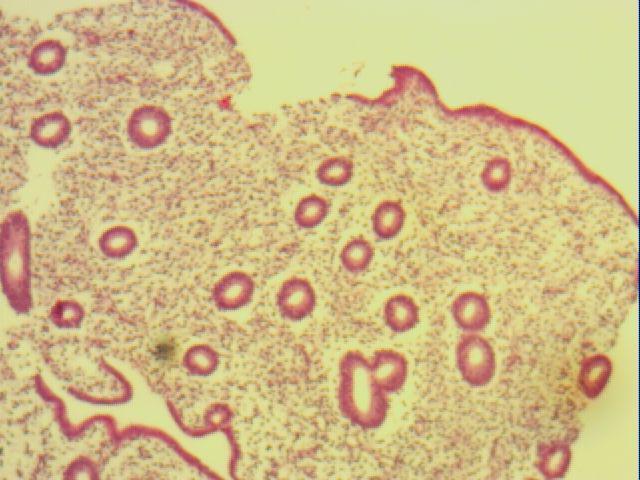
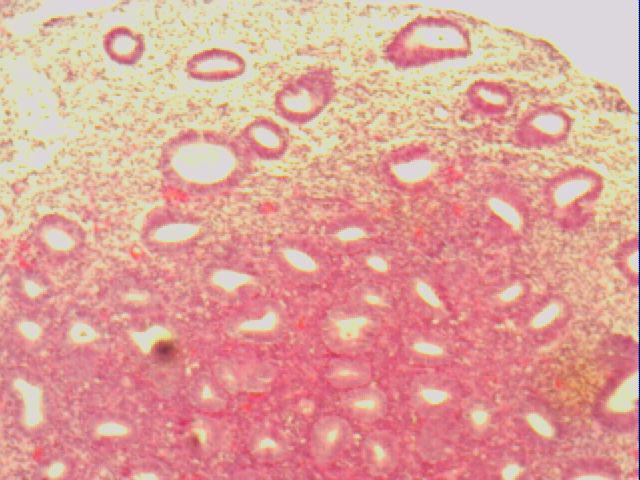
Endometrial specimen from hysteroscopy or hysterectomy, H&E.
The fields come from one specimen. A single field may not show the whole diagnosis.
Appearances are of an endometrial polyp.